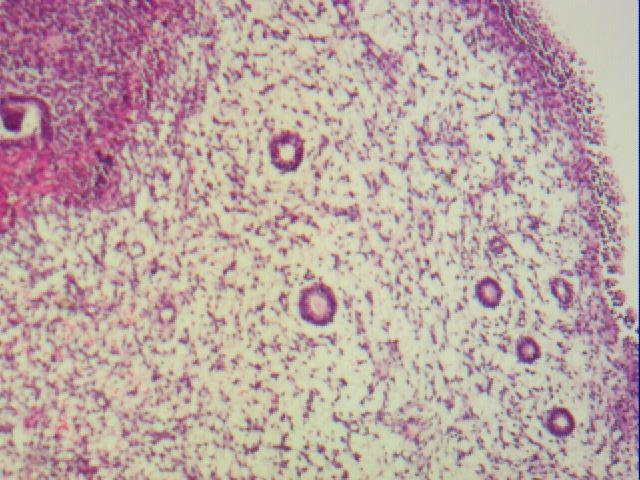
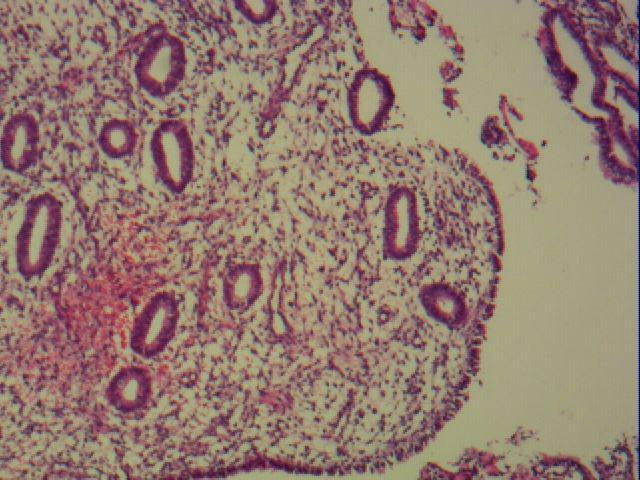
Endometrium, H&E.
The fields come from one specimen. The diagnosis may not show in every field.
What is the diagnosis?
Normal proliferative endometrium.